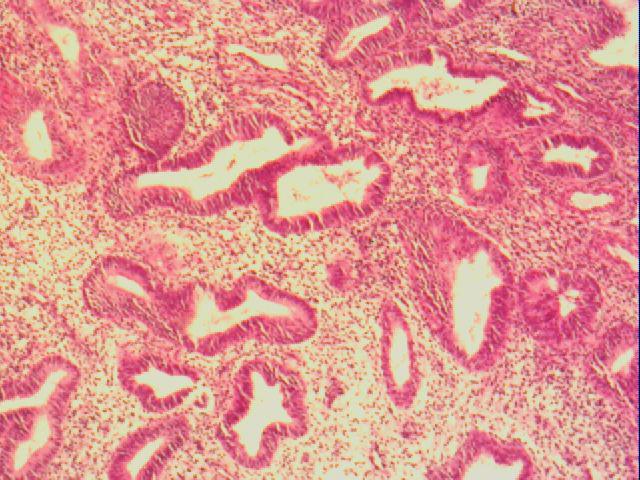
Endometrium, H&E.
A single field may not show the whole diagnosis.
Appearances are of proliferative-phase endometrium.